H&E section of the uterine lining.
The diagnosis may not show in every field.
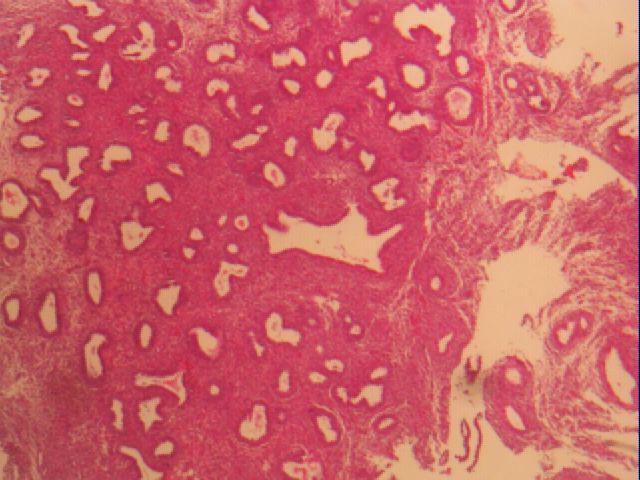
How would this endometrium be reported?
Endometrial polyp.